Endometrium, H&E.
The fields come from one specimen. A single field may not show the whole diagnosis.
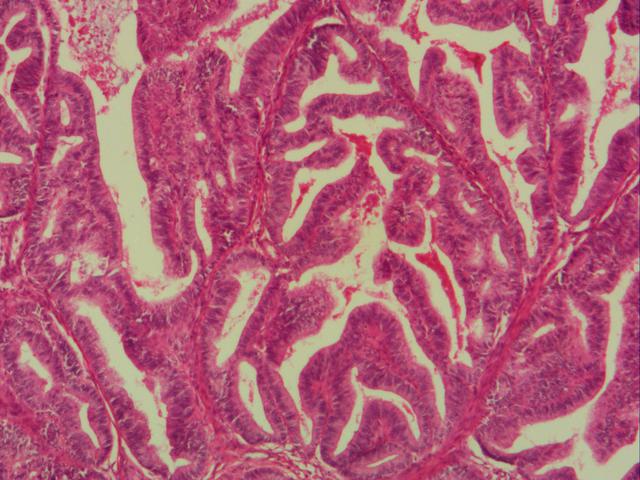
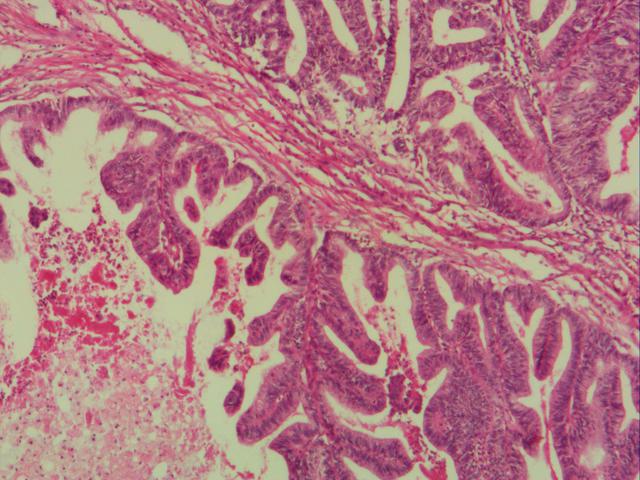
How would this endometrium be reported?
Adenocarcinoma of the endometrium.